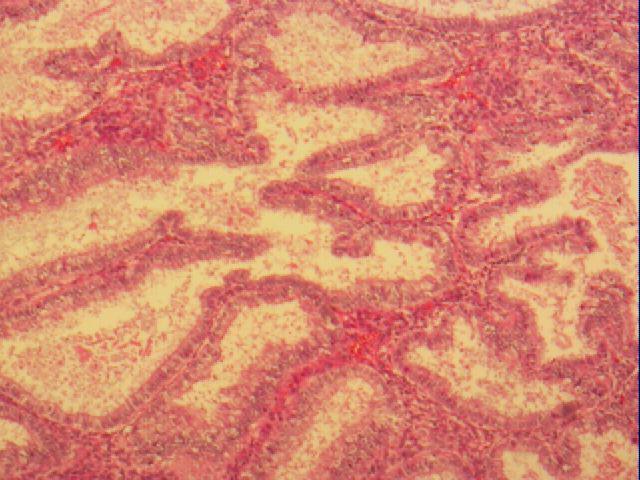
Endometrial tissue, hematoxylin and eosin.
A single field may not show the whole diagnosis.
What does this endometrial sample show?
Secretory-phase endometrium.